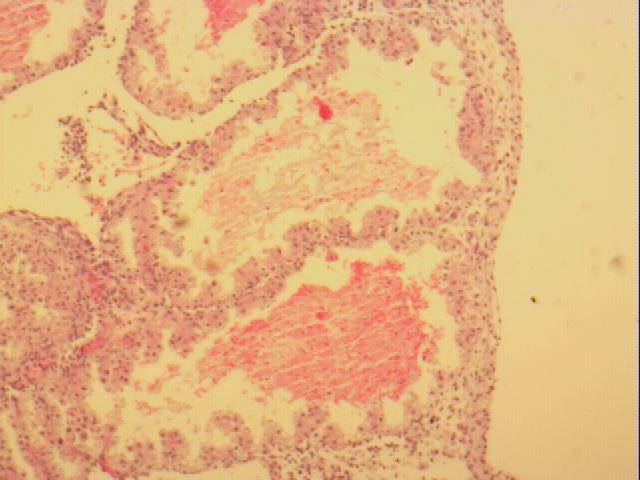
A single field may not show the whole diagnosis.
Endometrial specimen from hysteroscopy or hysterectomy, H&E.
Diagnosis: secretory-phase endometrium.